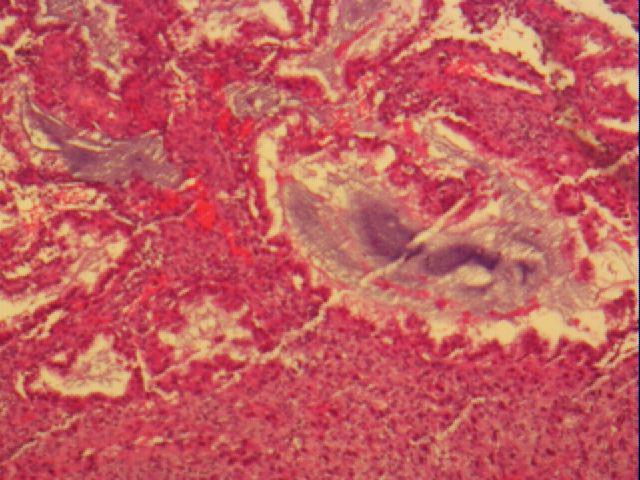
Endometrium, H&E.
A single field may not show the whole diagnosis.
Diagnosis: normal secretory endometrium.